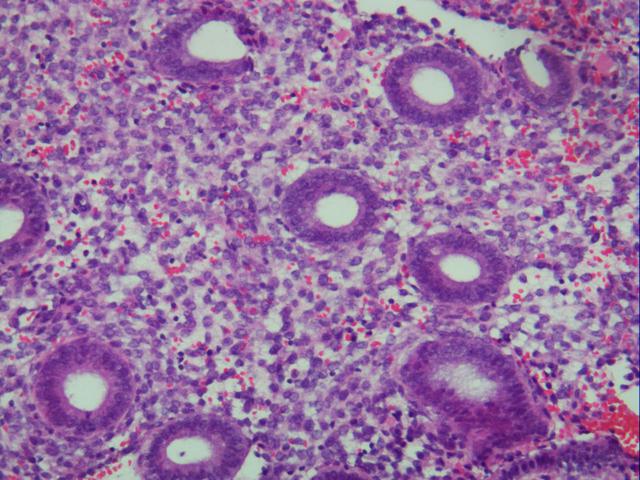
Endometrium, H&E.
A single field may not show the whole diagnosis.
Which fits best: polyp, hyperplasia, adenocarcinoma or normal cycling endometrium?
Normal cycling endometrium.
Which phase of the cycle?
Proliferative.